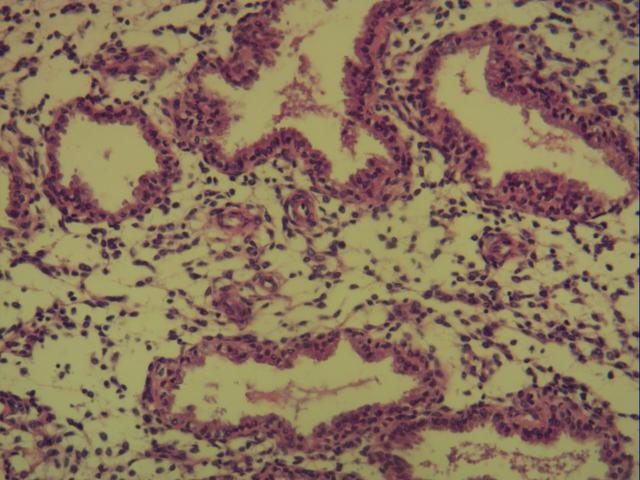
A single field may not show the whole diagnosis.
H&E section of the uterine lining.
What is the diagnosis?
Secretory-phase endometrium.